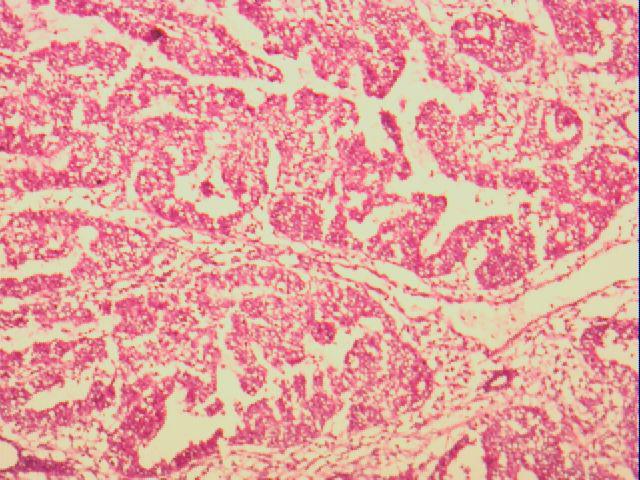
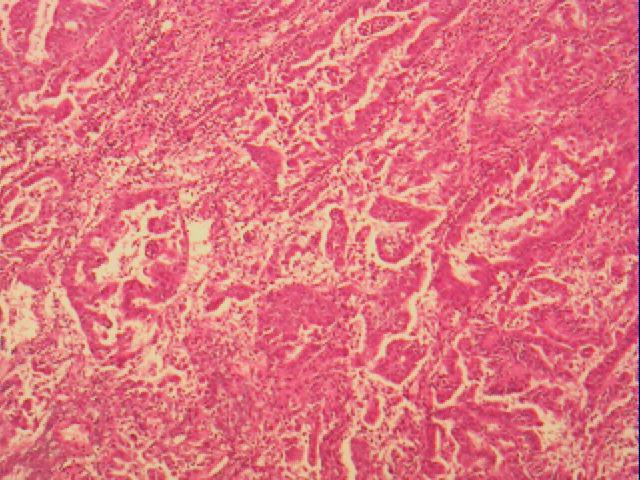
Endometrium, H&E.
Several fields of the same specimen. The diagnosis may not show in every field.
Impression: adenocarcinoma of the endometrium.